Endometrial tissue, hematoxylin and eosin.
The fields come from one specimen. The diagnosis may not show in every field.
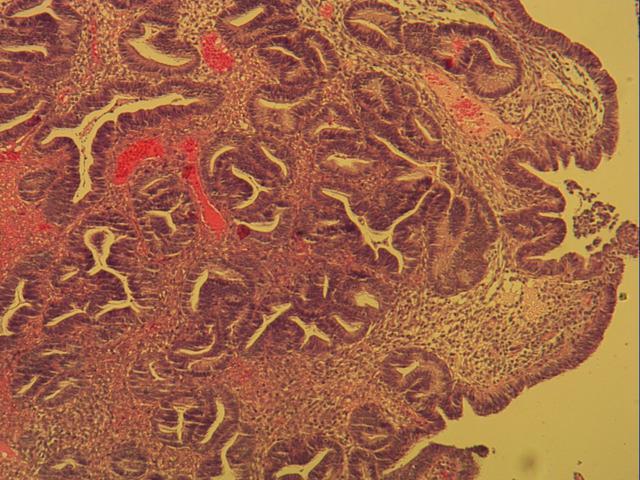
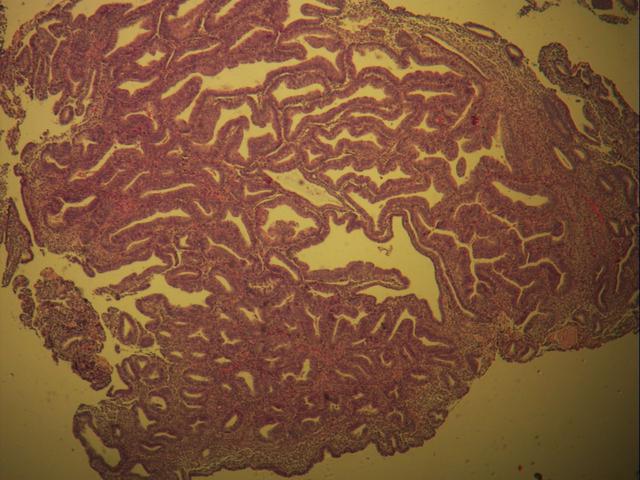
Appearances are of endometrial hyperplasia, complex pattern.